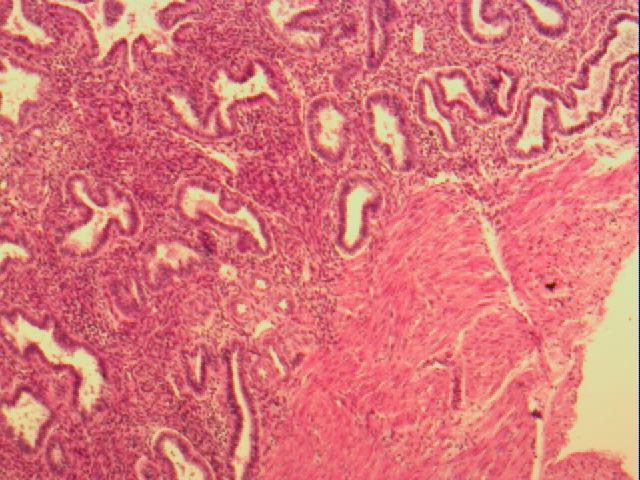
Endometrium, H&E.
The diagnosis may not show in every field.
Impression: secretory-phase endometrium.